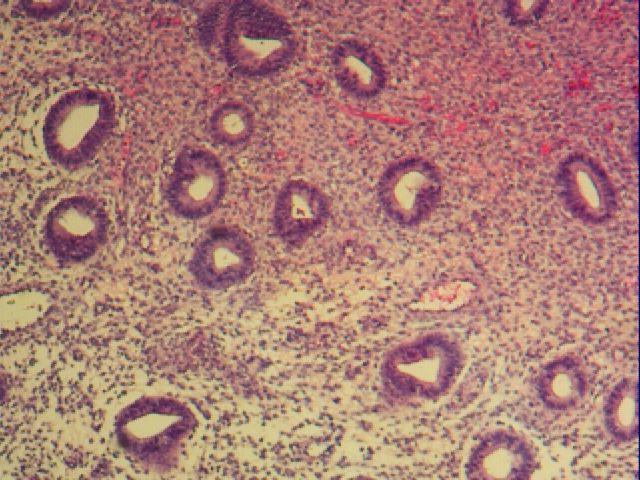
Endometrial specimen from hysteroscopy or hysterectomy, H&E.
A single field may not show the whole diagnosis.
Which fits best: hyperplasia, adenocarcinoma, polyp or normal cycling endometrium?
Normal cycling endometrium.
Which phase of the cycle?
Proliferative.